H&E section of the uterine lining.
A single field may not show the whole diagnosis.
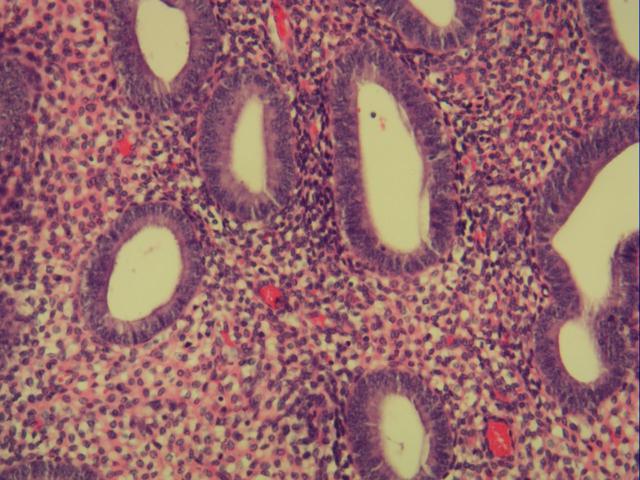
Impression: proliferative-phase endometrium.